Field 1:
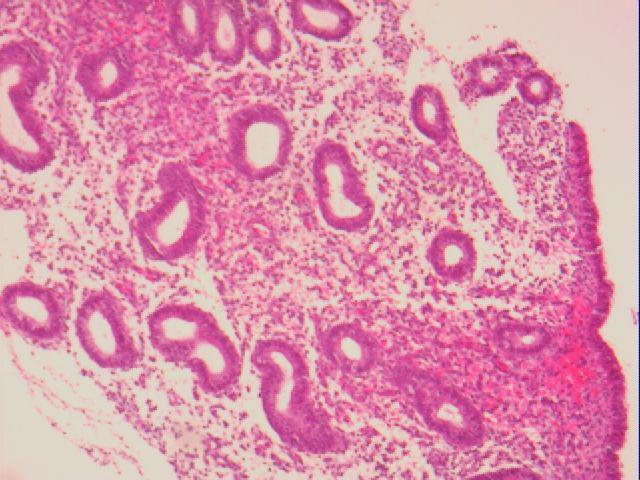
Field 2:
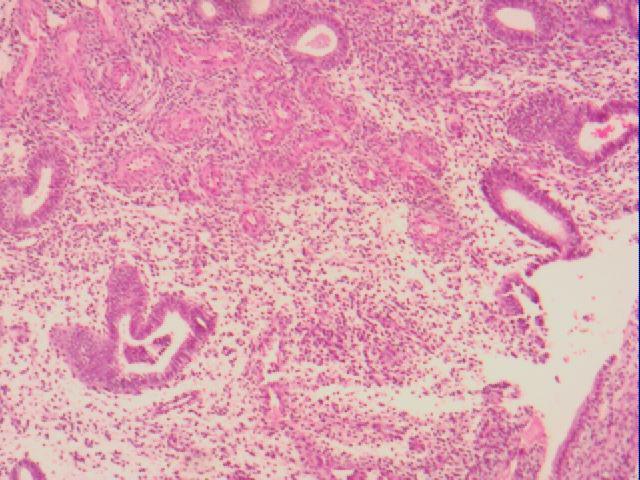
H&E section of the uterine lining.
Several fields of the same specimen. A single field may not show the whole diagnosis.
Diagnosis: benign endometrial polyp.